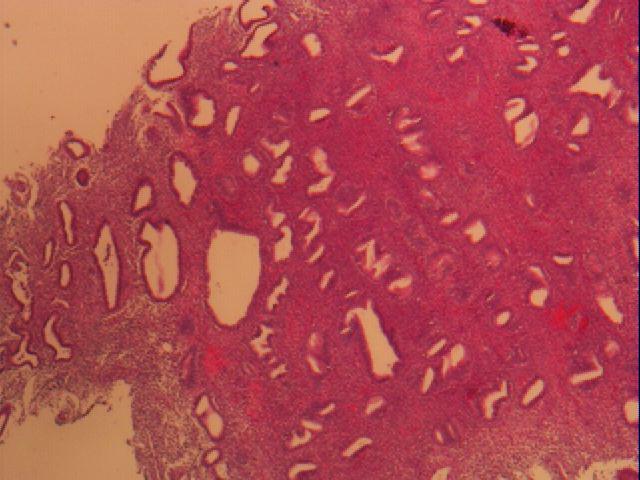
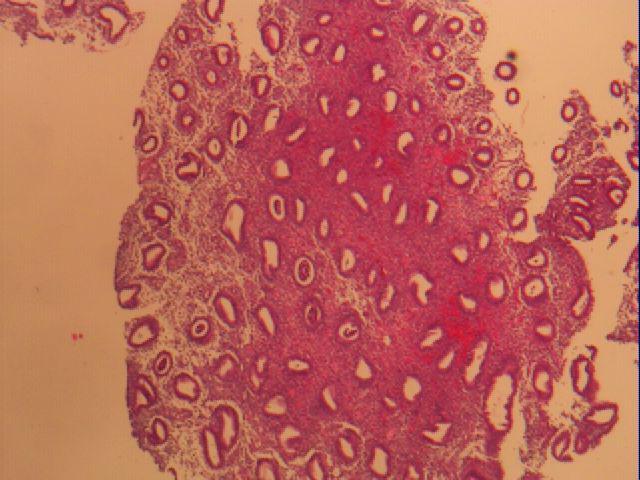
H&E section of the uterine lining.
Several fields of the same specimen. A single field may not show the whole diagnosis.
The tissue shows a benign endometrial polyp.